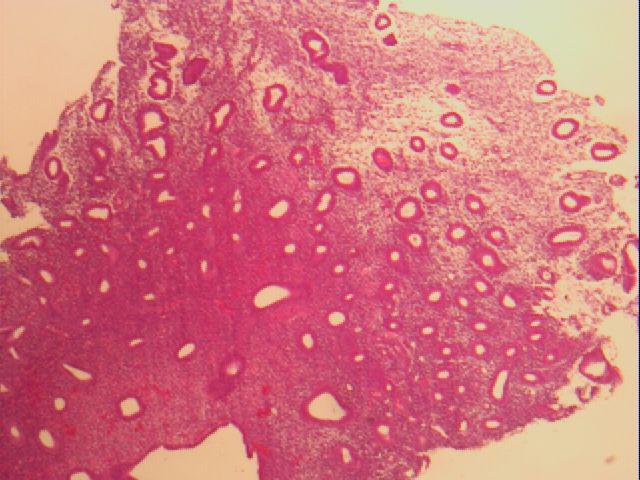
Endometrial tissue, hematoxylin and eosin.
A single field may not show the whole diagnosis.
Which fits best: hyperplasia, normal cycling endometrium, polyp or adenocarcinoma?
Polyp.